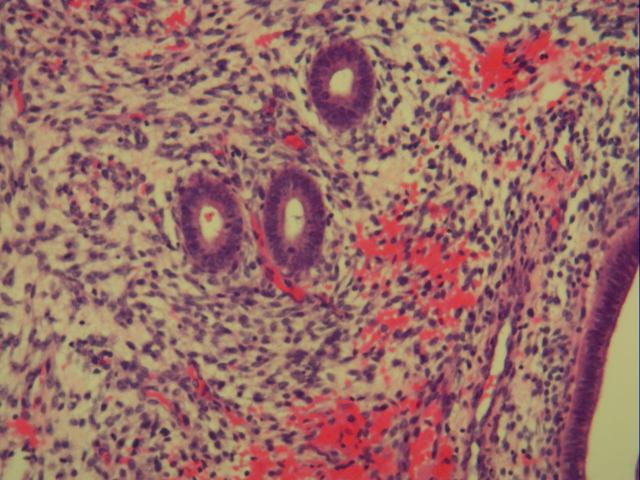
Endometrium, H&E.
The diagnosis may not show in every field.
Impression: proliferative-phase endometrium.